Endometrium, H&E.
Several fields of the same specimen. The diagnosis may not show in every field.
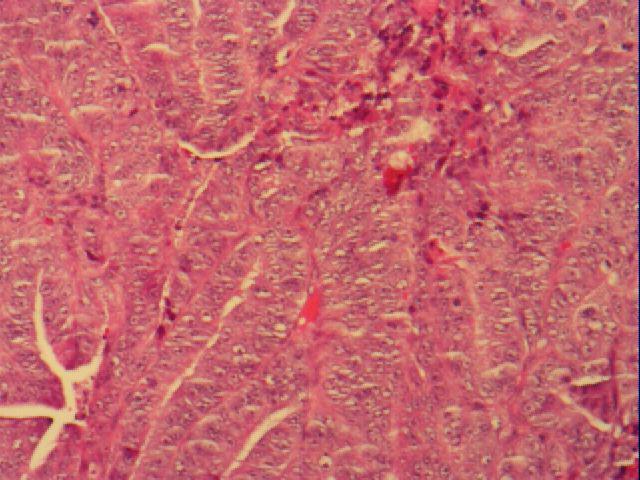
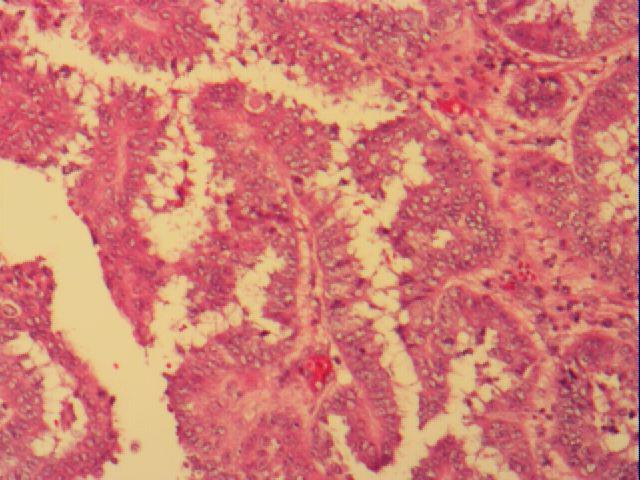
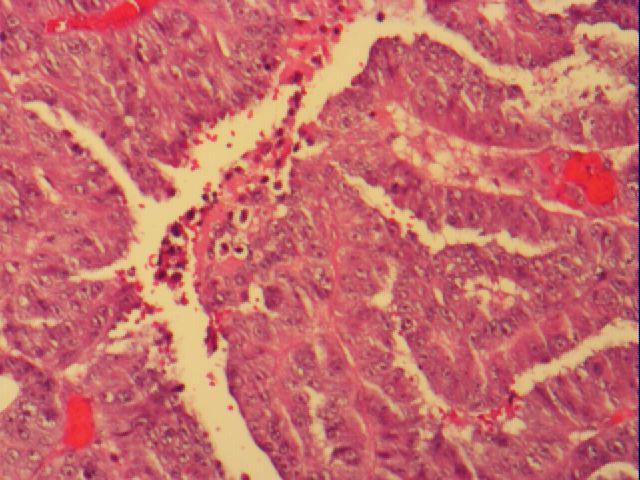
Diagnosis: adenocarcinoma of the endometrium.